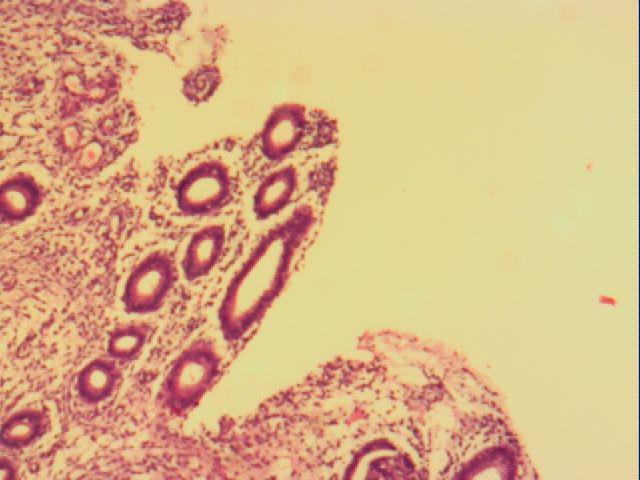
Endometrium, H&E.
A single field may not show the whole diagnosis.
Diagnosis: normal endometrium, proliferative (follicular) phase.